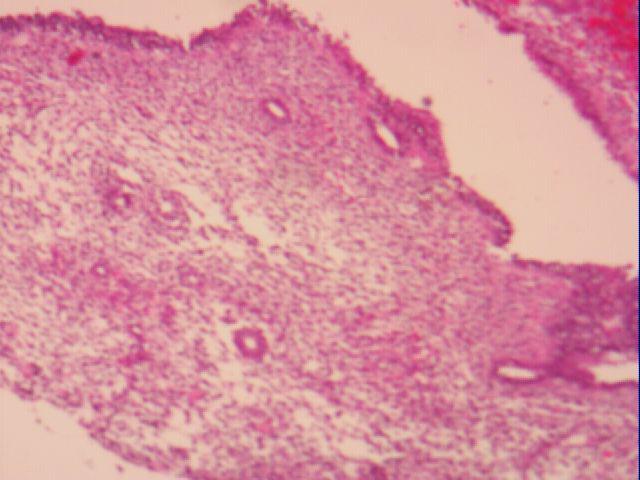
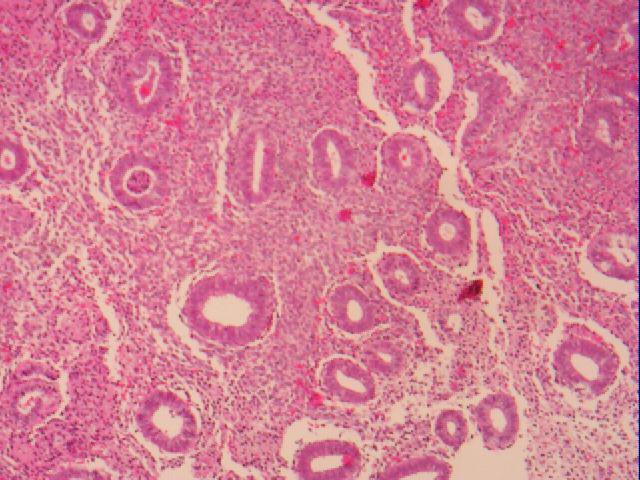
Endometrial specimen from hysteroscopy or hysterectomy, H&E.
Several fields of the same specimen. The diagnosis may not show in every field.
The tissue shows a benign endometrial polyp.